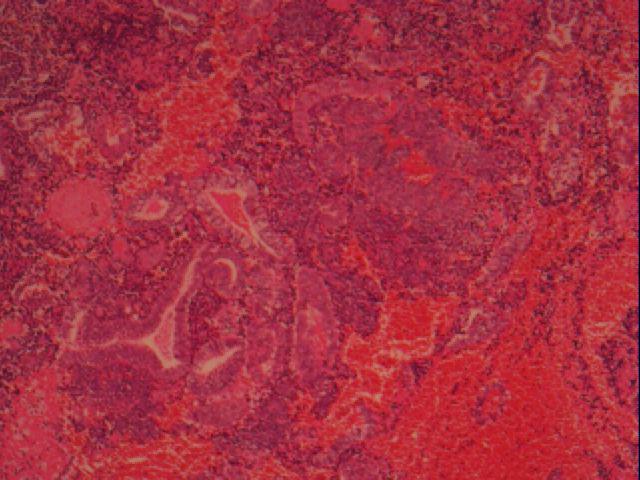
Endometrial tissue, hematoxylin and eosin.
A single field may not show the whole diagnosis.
Appearances are of endometrial hyperplasia, complex pattern.